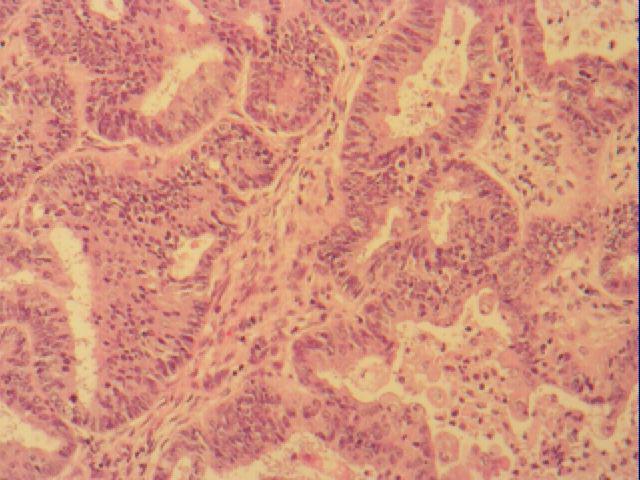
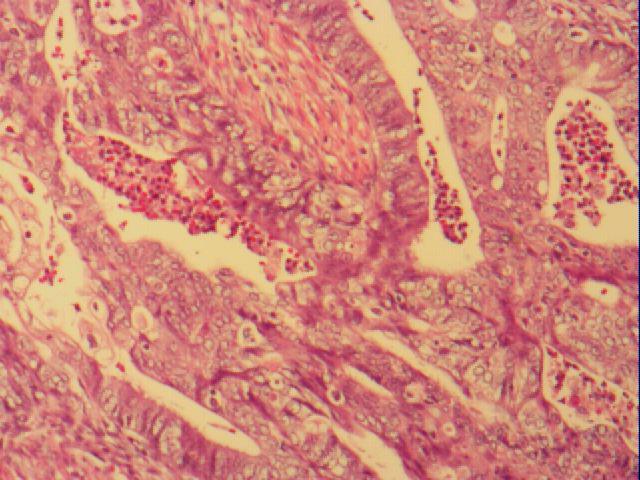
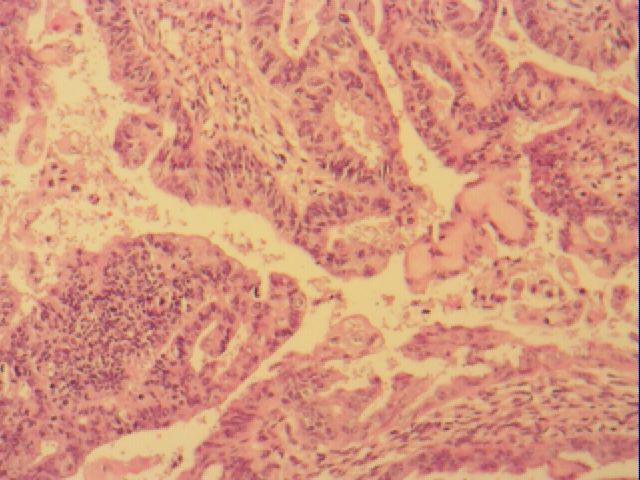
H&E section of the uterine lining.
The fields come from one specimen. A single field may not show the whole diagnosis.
Impression: endometrial adenocarcinoma.